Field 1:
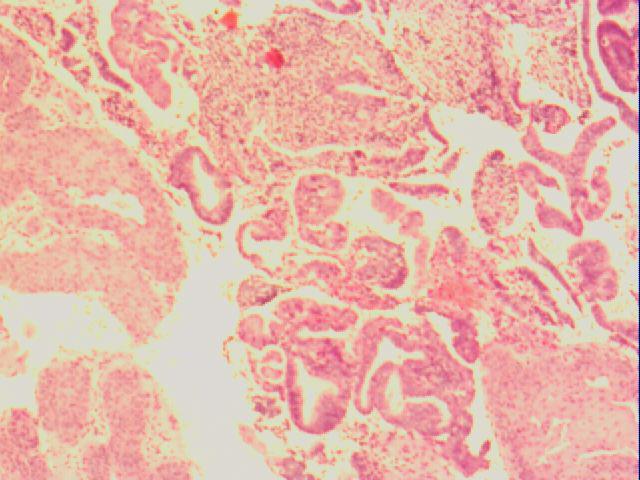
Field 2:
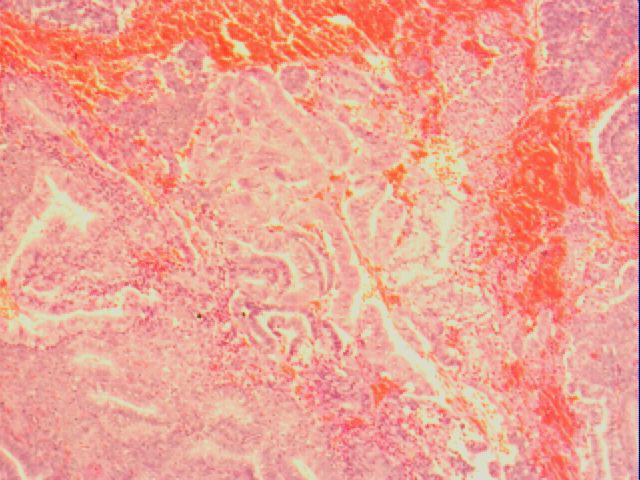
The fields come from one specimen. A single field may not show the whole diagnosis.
Endometrial tissue, hematoxylin and eosin.
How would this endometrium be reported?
Complex endometrial hyperplasia.